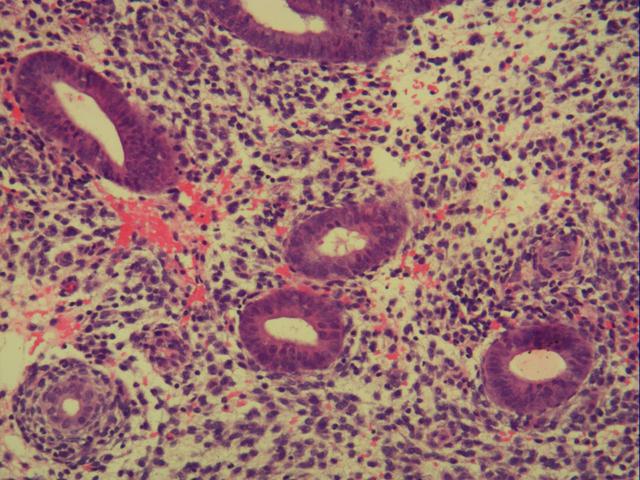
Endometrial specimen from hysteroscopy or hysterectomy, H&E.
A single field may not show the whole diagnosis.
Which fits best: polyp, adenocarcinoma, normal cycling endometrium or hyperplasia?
Normal cycling endometrium.
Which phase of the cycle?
Proliferative.